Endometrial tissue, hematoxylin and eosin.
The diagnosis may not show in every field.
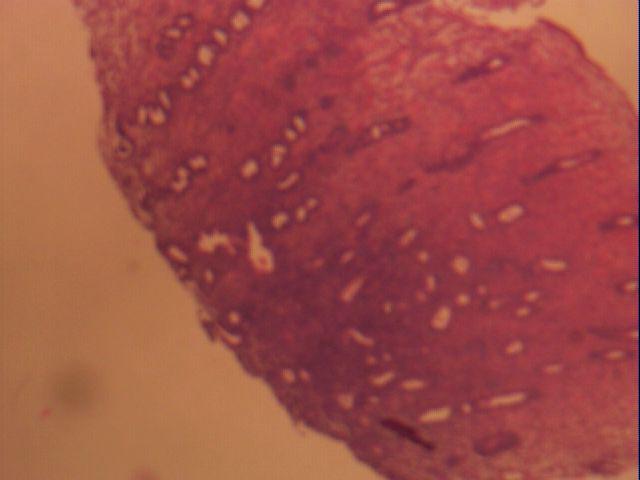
The tissue shows an endometrial polyp.